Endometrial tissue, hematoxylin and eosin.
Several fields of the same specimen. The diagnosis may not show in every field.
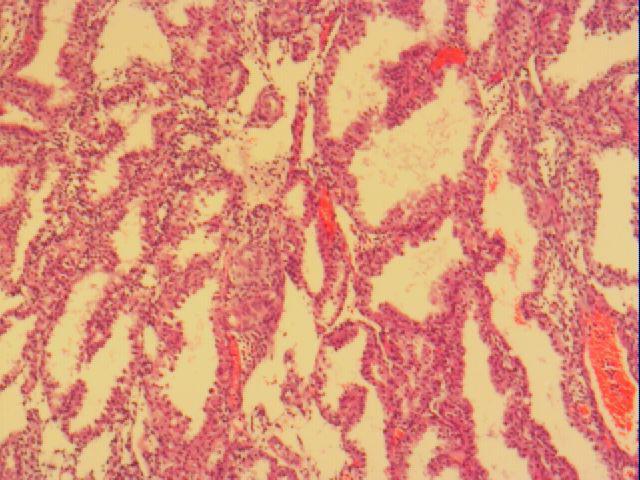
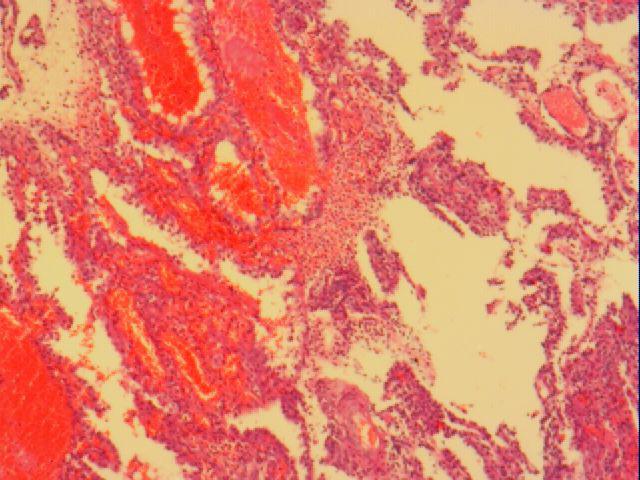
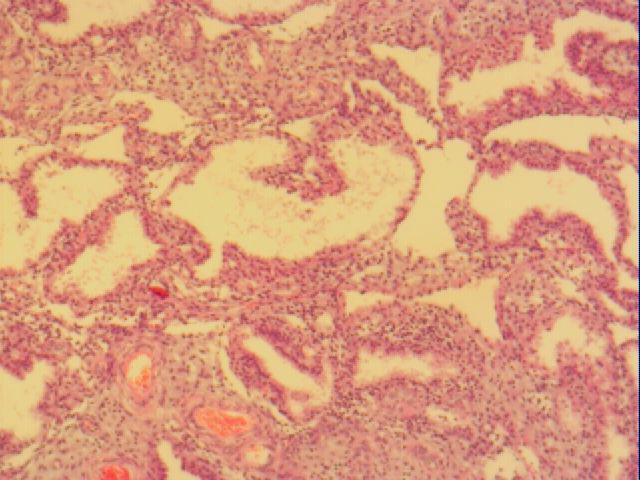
Diagnosis: normal secretory endometrium.